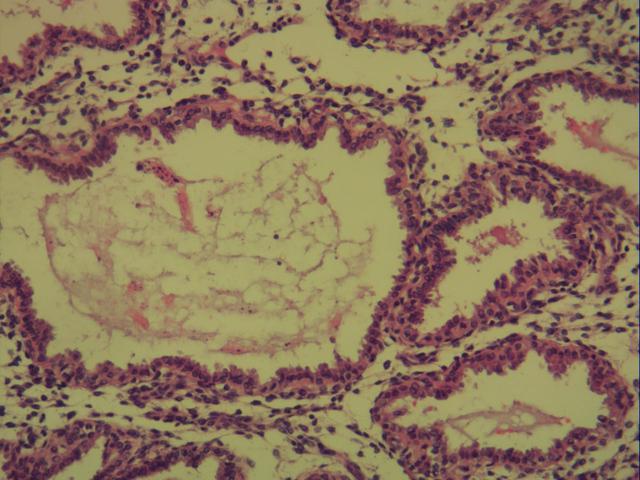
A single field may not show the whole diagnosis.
H&E section of the uterine lining.
Impression: normal endometrium, secretory (luteal) phase.